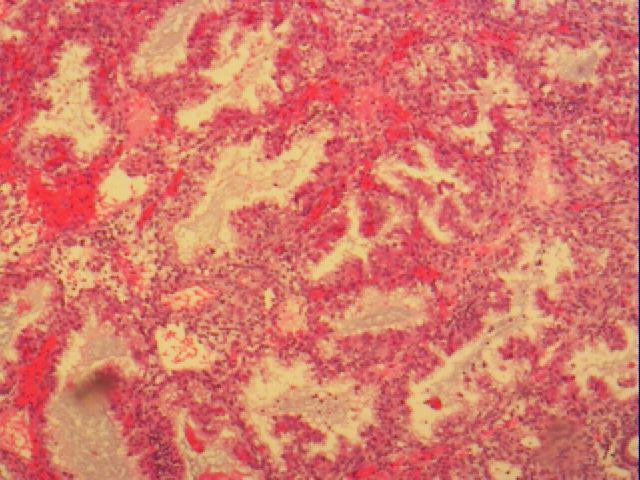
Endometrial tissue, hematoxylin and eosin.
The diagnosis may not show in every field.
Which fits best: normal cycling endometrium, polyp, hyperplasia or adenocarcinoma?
Normal cycling endometrium.
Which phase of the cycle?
Secretory.